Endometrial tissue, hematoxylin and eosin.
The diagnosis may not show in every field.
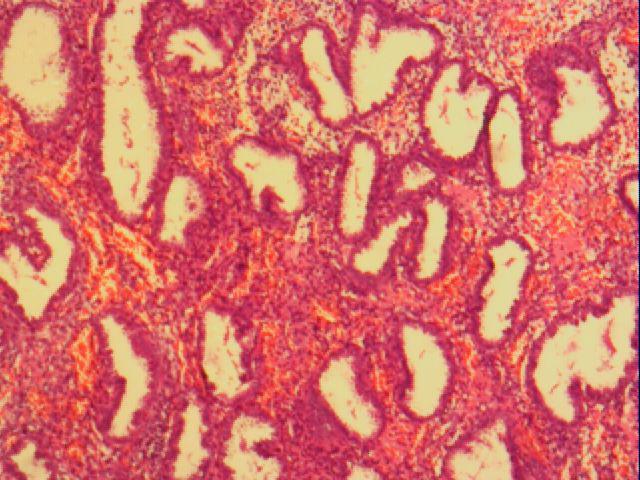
The tissue shows normal endometrium, secretory (luteal) phase.